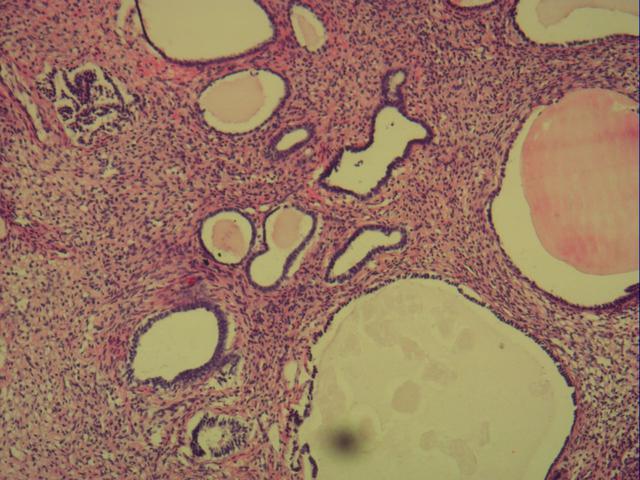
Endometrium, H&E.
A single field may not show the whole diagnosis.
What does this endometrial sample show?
Benign endometrial polyp.